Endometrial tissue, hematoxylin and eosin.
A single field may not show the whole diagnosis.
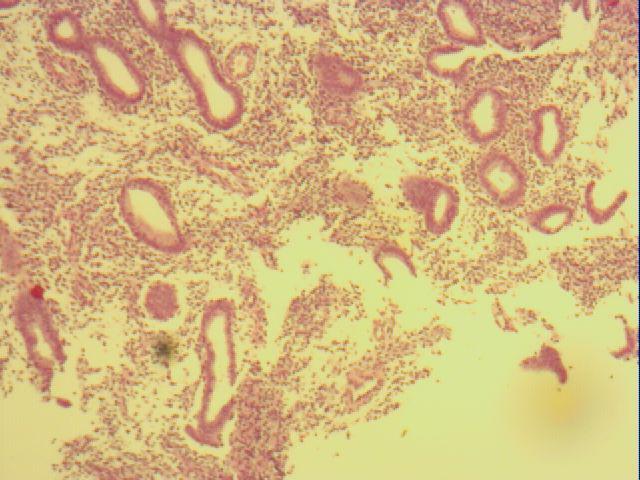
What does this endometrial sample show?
Benign endometrial polyp.